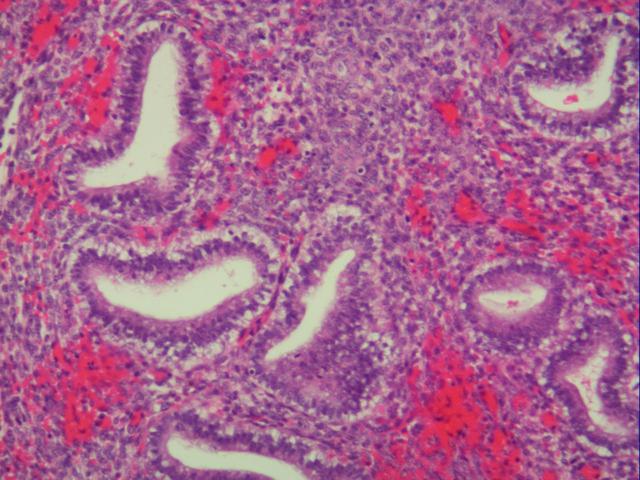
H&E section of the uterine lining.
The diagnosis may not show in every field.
Impression: normal endometrium, secretory (luteal) phase.